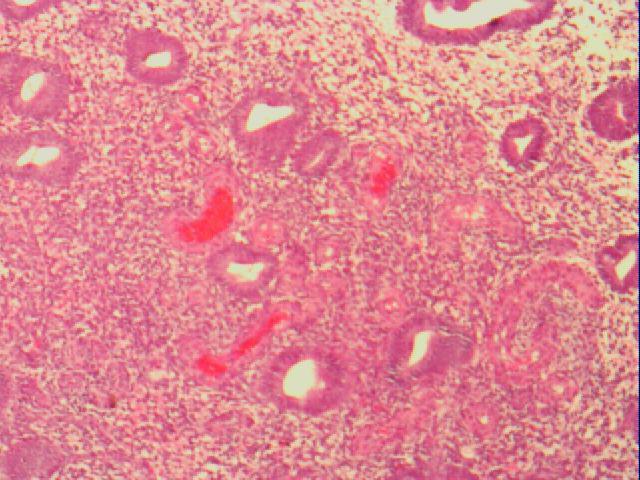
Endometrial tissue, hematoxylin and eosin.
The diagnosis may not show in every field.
Appearances are of an endometrial polyp.